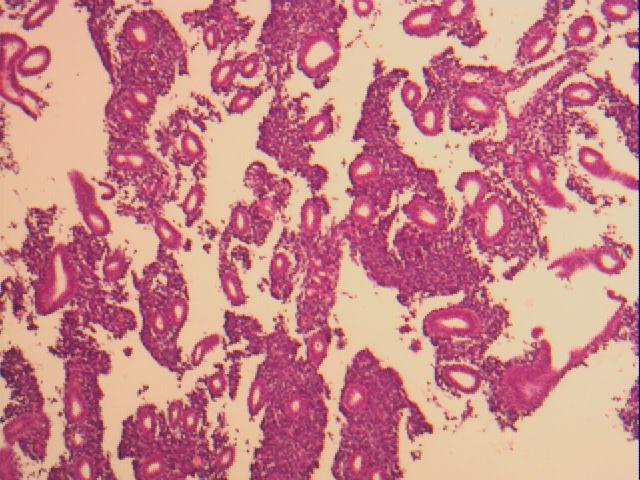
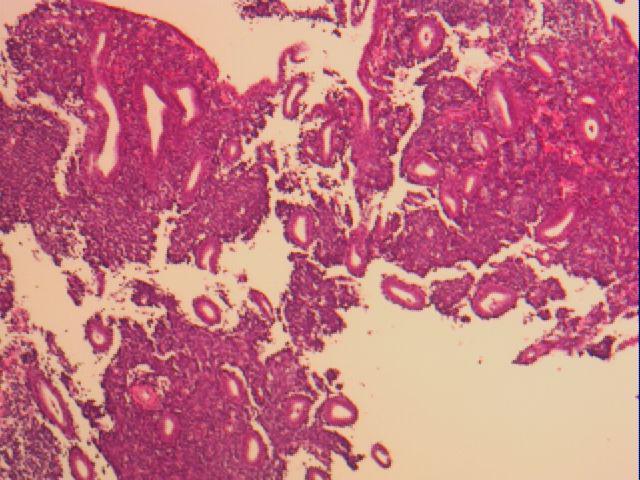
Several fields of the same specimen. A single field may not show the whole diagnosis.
Endometrial specimen from hysteroscopy or hysterectomy, H&E.
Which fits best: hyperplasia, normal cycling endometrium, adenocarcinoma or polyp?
Normal cycling endometrium.
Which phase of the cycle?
Proliferative.